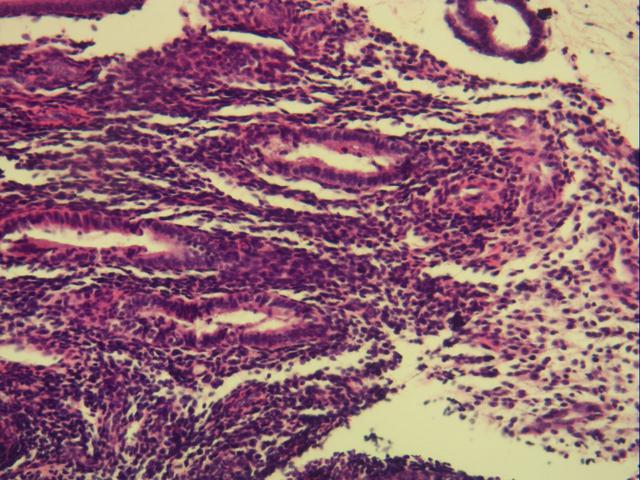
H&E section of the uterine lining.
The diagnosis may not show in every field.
Diagnosis: benign endometrial polyp.